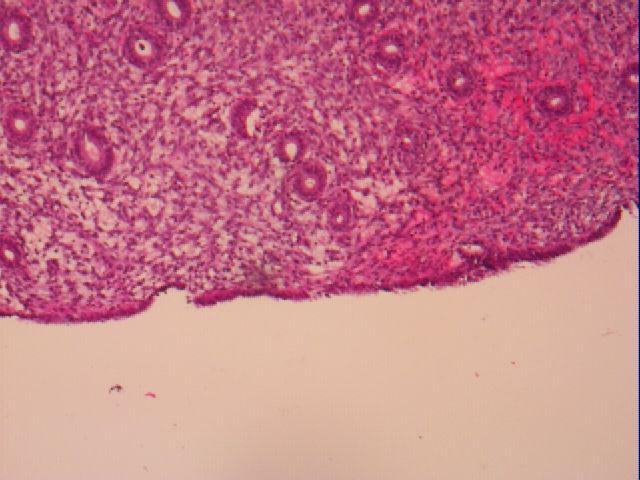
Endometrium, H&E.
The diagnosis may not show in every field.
Diagnosis: endometrial polyp.